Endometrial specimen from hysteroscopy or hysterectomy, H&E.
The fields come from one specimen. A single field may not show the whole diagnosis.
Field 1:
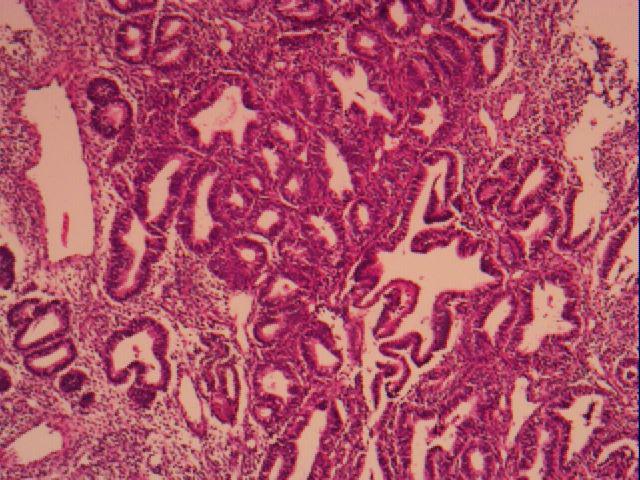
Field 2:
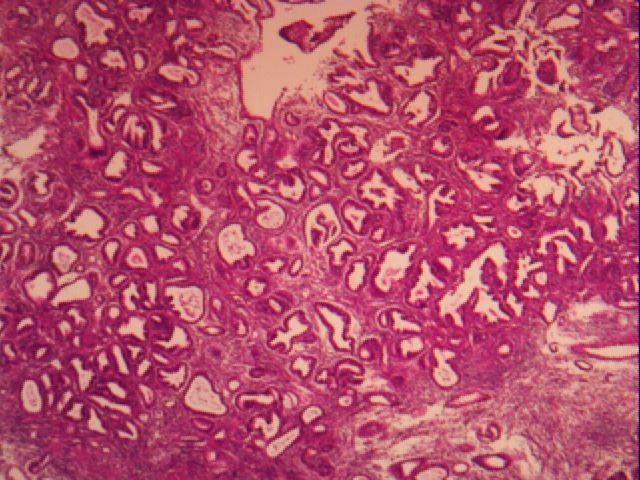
Diagnosis: endometrial hyperplasia, complex pattern.